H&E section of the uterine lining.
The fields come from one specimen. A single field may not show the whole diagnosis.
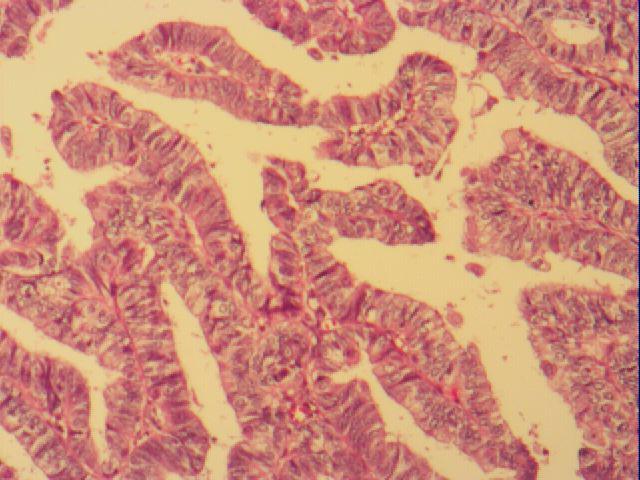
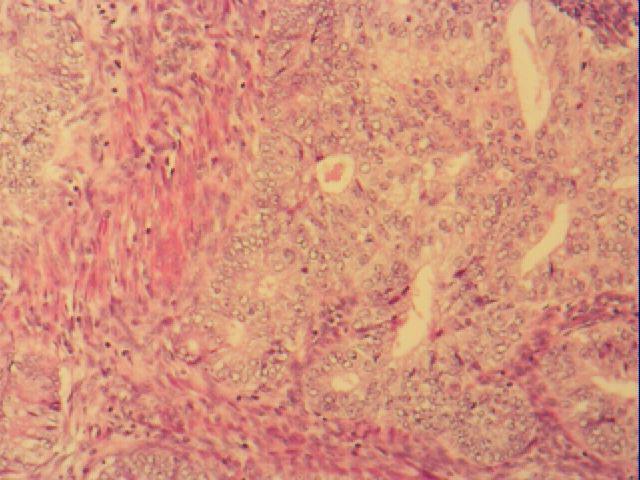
Appearances are of adenocarcinoma of the endometrium.